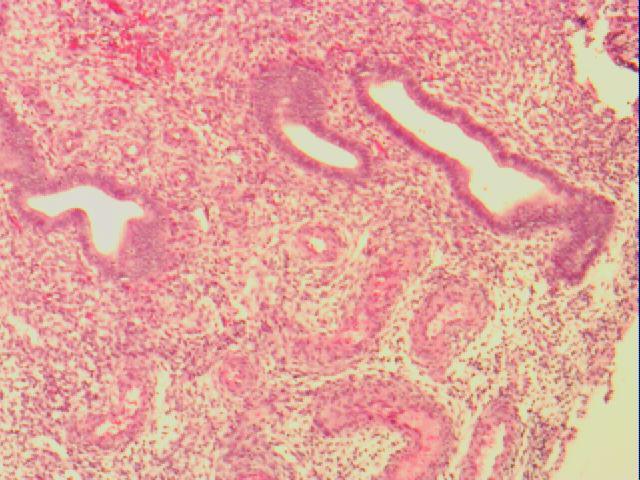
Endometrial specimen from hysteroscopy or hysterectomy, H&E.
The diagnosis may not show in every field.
The findings are those of a benign endometrial polyp.